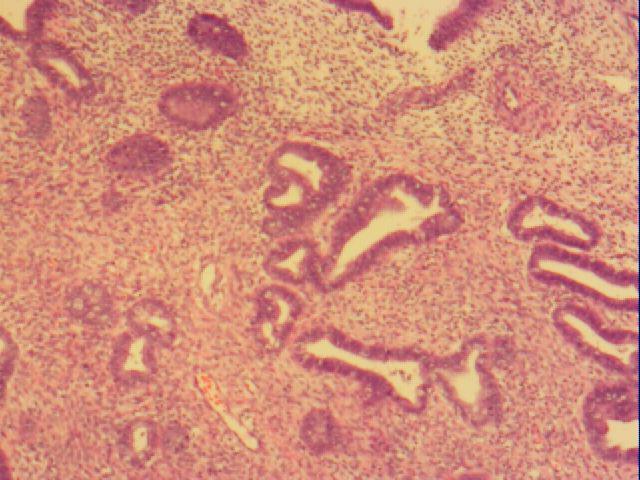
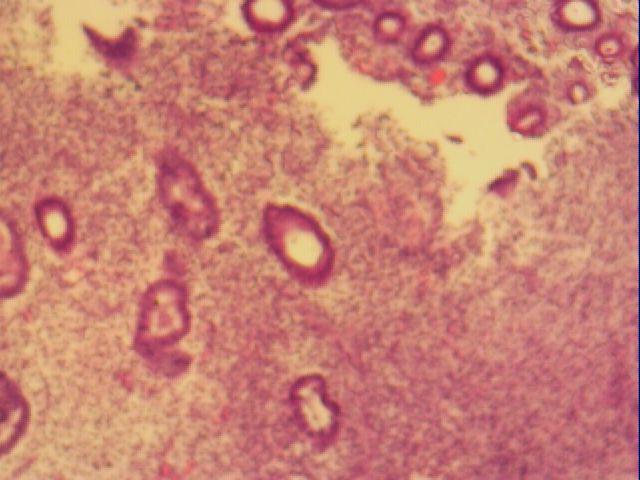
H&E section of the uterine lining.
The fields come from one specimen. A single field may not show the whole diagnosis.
Impression: benign endometrial polyp.